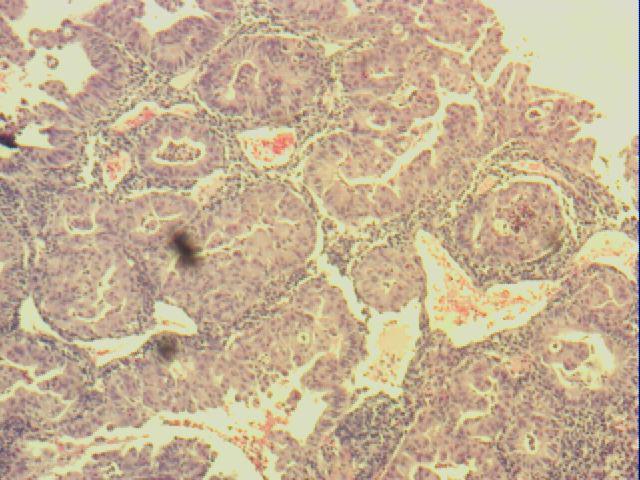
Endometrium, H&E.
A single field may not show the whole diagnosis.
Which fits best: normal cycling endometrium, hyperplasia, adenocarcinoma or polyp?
Hyperplasia.
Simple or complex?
Complex.